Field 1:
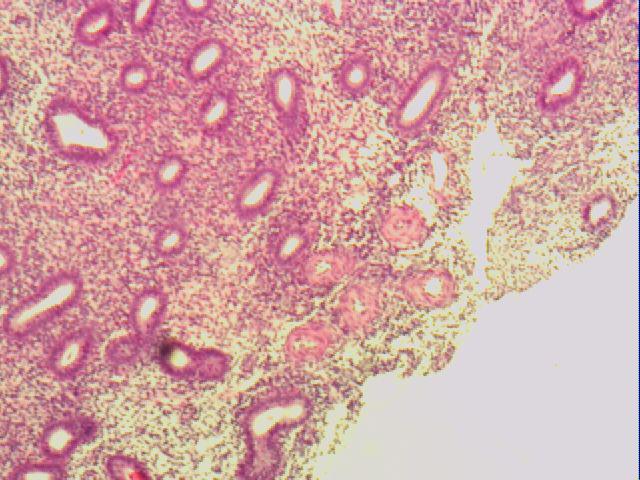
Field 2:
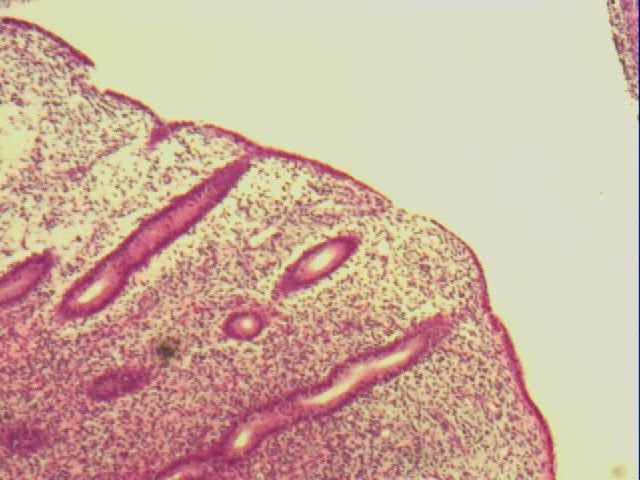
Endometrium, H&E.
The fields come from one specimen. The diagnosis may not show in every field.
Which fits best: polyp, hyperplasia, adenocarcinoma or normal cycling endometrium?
Normal cycling endometrium.
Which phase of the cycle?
Proliferative.